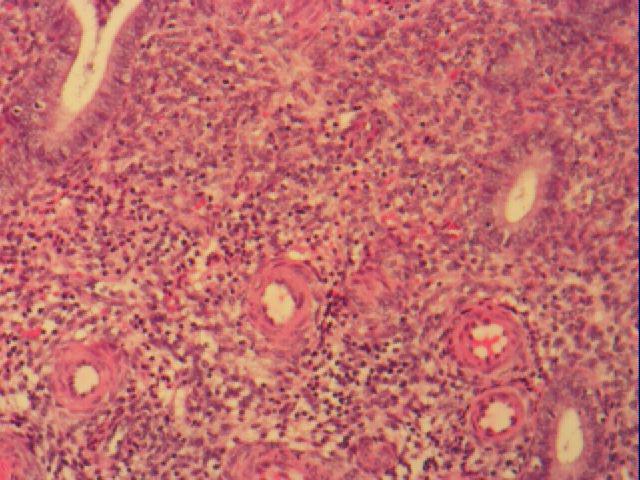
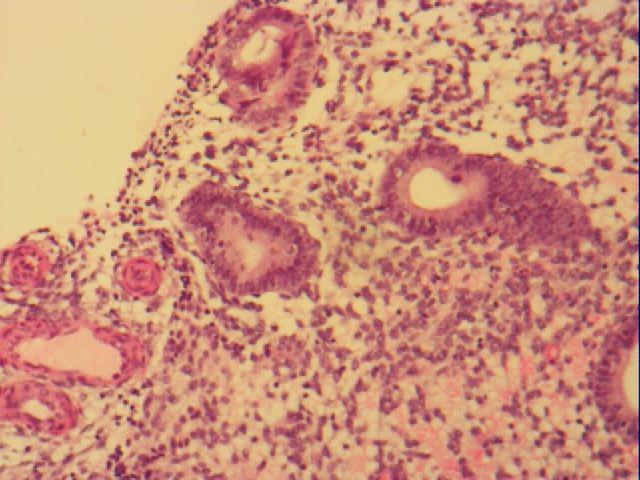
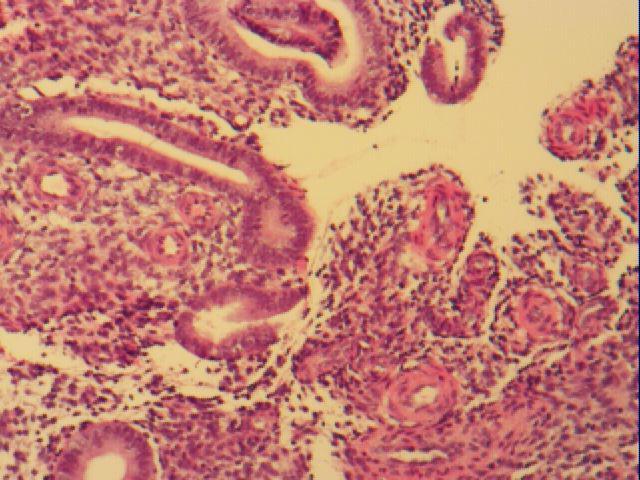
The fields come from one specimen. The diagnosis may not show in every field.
Endometrial specimen from hysteroscopy or hysterectomy, H&E.
Impression: benign endometrial polyp.